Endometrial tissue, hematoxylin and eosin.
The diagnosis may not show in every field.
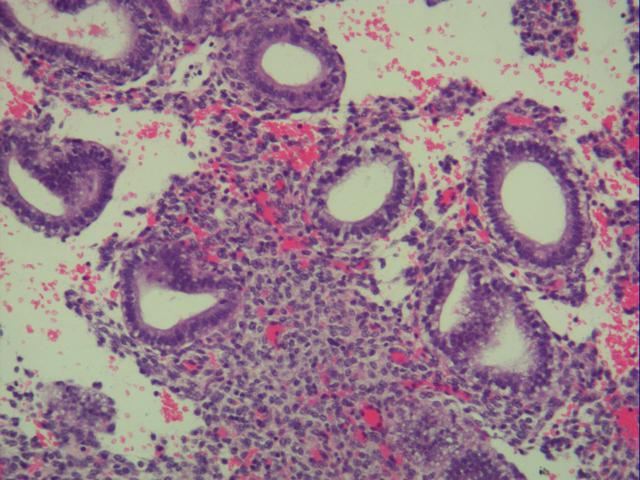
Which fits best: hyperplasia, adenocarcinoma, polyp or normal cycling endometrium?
Normal cycling endometrium.
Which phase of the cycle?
Secretory.